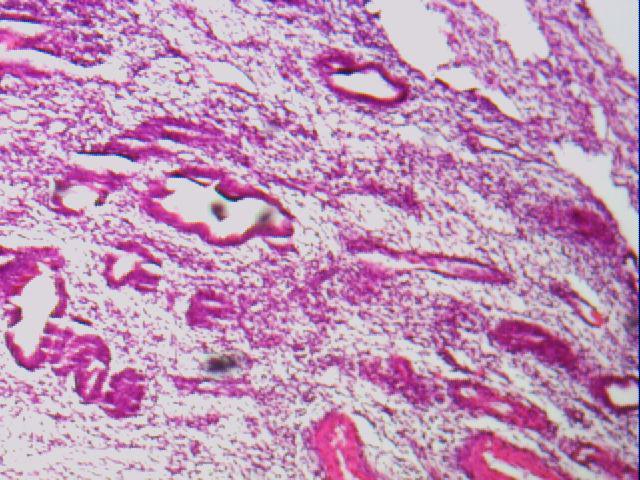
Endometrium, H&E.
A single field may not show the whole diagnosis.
The findings are those of a benign endometrial polyp.